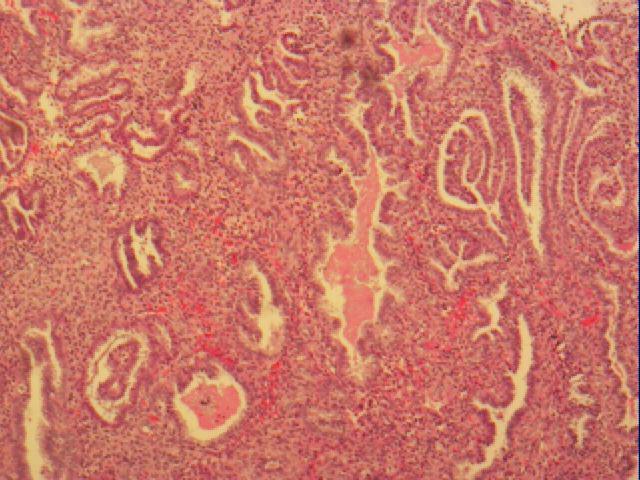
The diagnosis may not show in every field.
Endometrium, H&E.
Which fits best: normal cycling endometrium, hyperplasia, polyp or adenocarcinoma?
Normal cycling endometrium.
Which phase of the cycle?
Secretory.